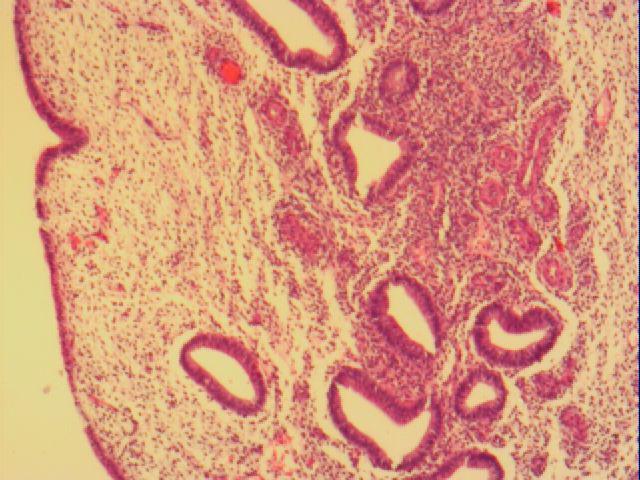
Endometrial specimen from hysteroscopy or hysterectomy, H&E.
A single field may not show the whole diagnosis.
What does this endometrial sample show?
Benign endometrial polyp.